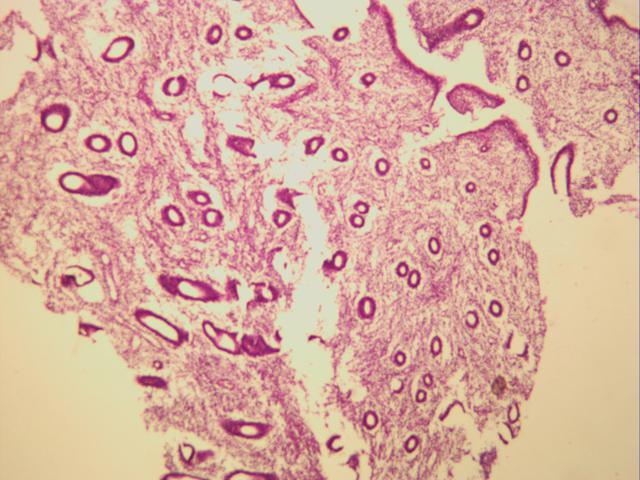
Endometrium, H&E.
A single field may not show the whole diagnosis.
The findings are those of proliferative-phase endometrium.